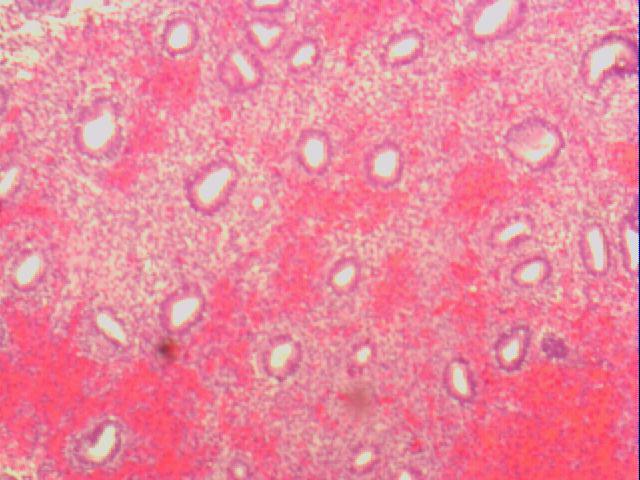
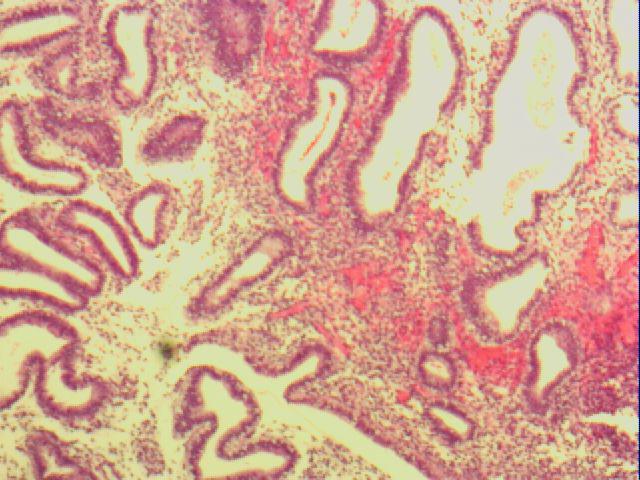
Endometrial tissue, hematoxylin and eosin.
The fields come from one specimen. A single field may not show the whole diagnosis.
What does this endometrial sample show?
Normal endometrium, proliferative (follicular) phase.